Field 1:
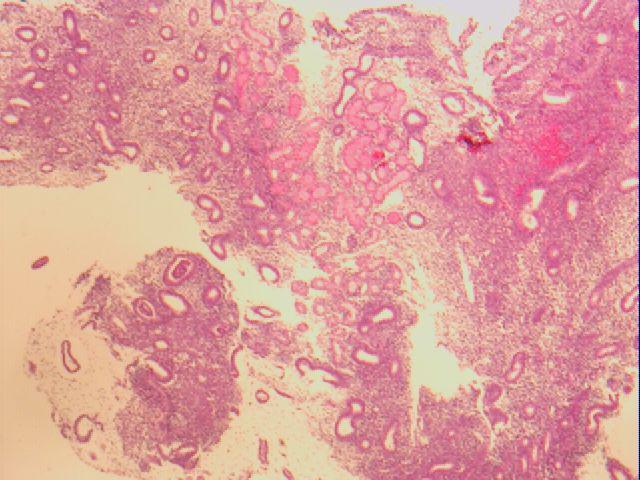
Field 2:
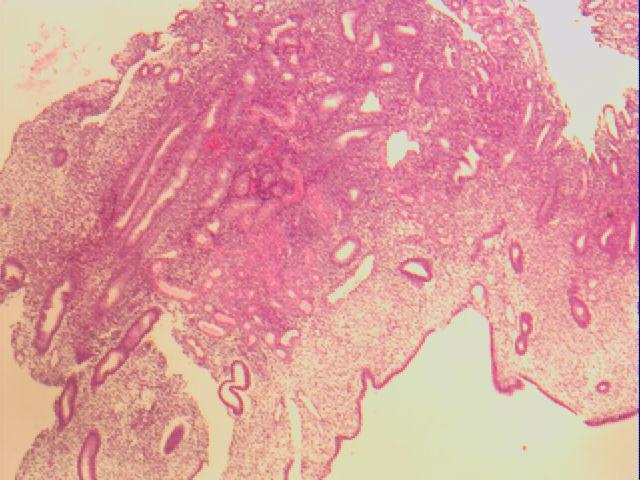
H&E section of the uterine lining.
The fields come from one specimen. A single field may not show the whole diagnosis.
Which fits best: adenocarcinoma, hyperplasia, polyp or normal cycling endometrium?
Polyp.